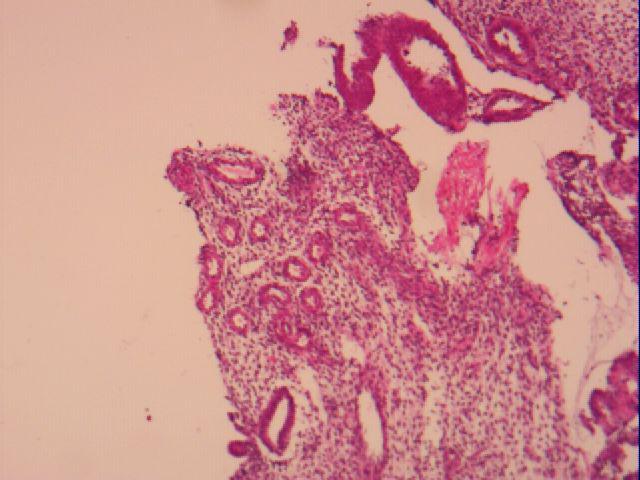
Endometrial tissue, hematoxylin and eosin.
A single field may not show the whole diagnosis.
Impression: endometrial polyp.